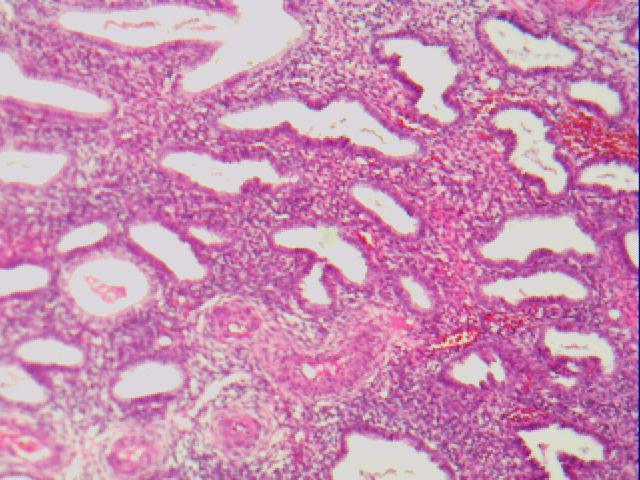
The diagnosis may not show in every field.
Endometrium, H&E.
Diagnosis: secretory-phase endometrium.